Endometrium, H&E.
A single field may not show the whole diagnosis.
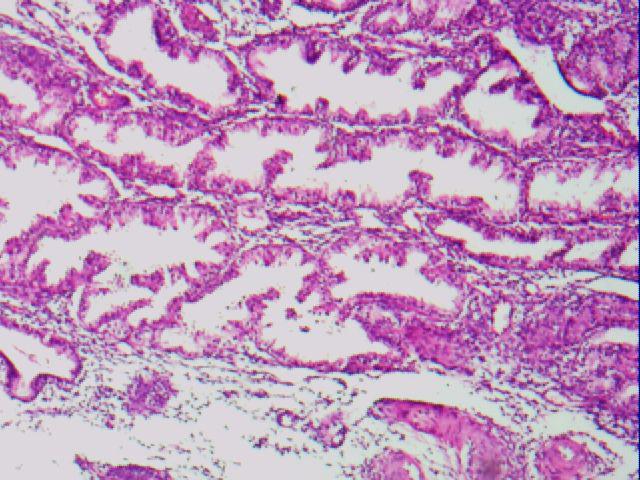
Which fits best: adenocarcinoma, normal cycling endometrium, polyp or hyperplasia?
Normal cycling endometrium.
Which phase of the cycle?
Secretory.